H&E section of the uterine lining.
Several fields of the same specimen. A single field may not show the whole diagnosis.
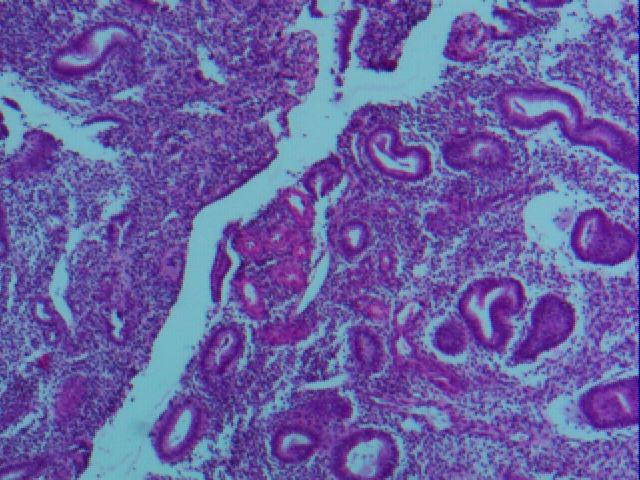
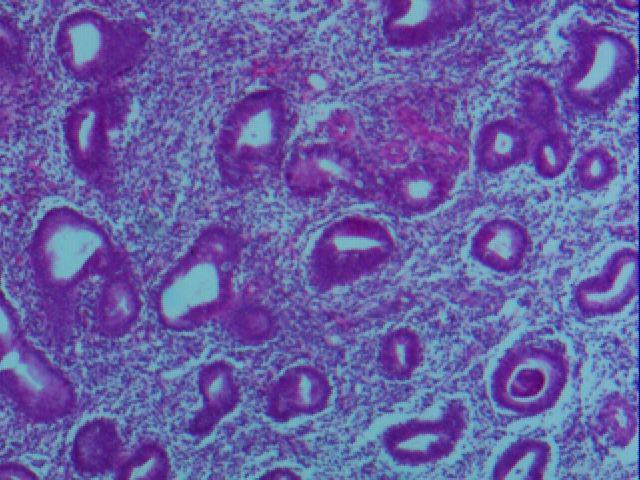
Appearances are of an endometrial polyp.